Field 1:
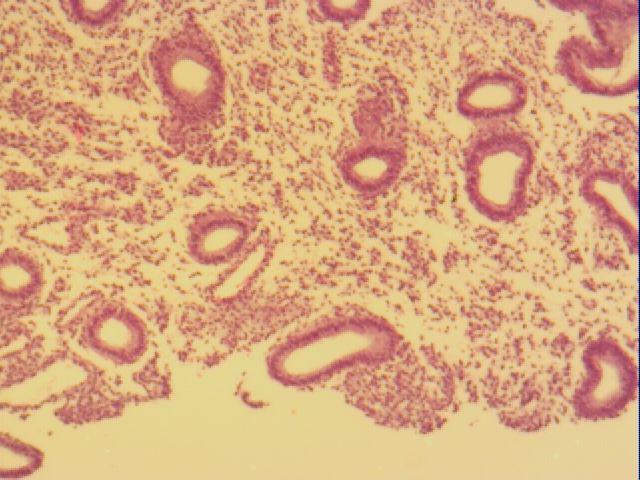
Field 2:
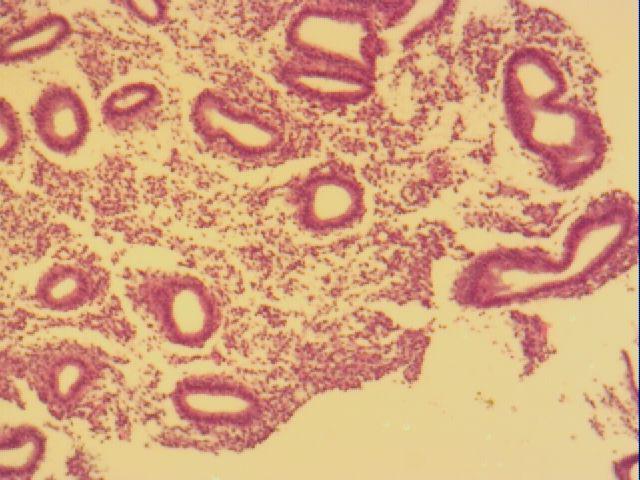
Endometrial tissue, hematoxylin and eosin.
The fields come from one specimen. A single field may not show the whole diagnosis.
Impression: normal proliferative endometrium.